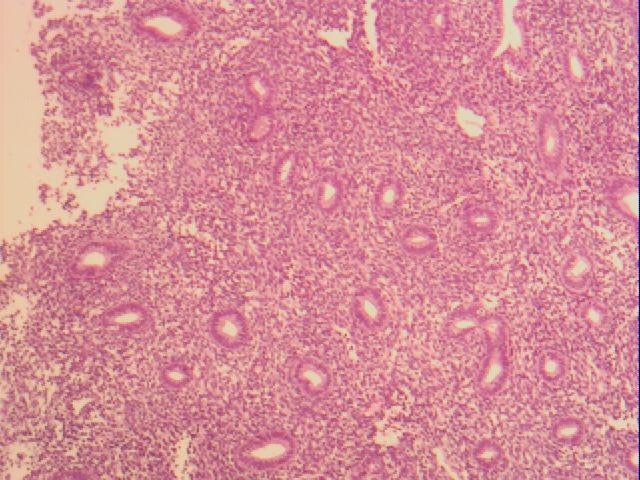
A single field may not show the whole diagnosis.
Endometrium, H&E.
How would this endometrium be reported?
Normal endometrium, proliferative (follicular) phase.